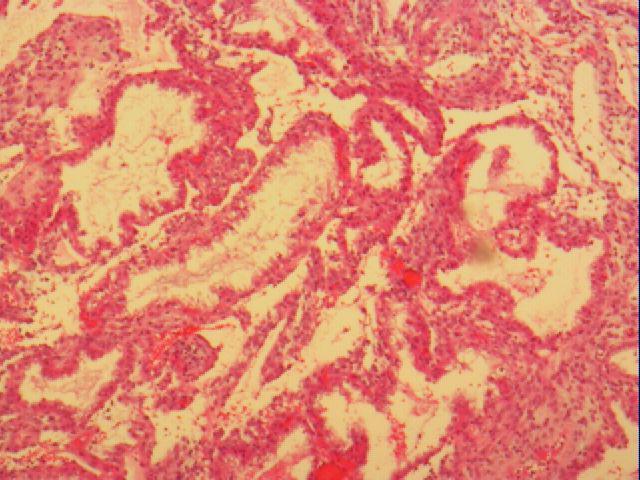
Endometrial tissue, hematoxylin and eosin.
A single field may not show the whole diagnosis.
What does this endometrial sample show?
Normal secretory endometrium.